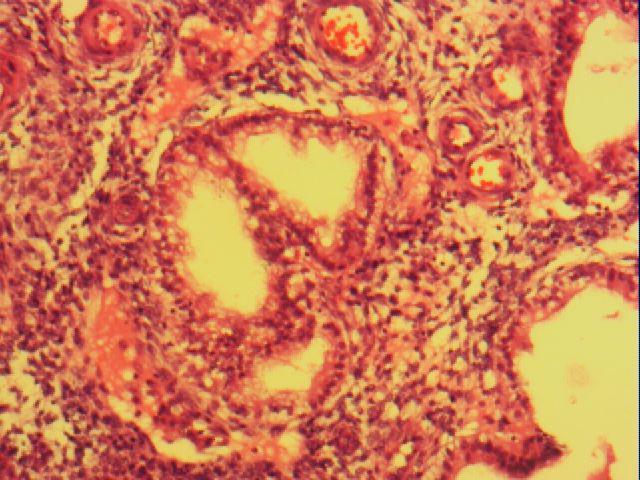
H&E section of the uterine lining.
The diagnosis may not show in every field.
Appearances are of normal endometrium, secretory (luteal) phase.